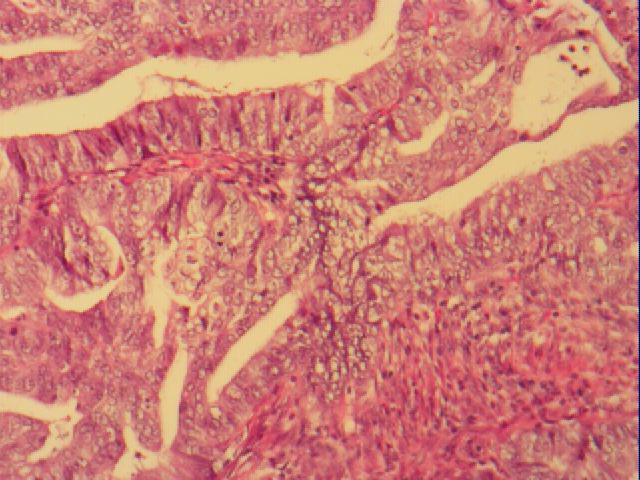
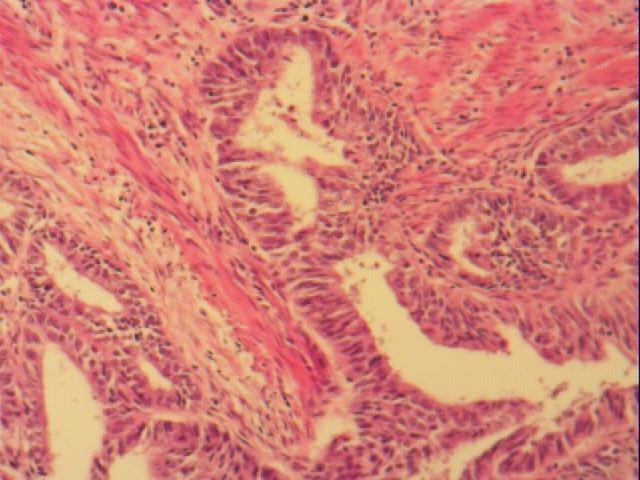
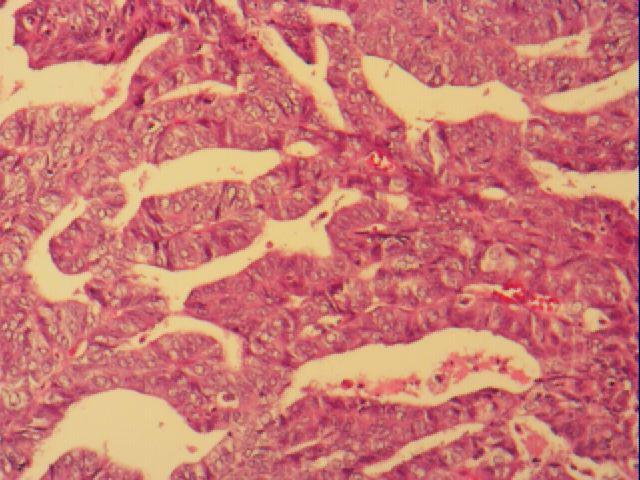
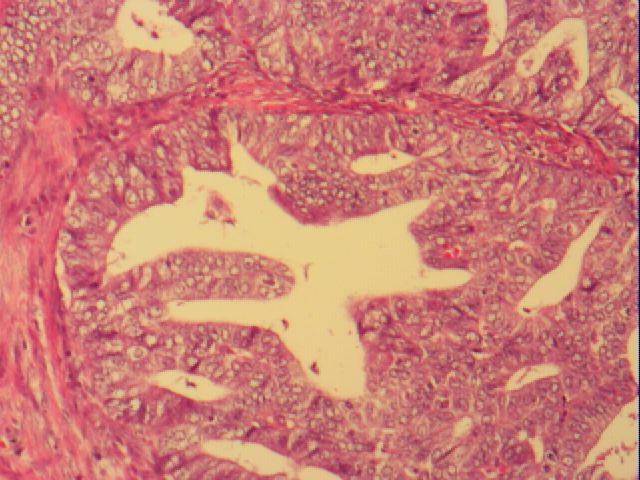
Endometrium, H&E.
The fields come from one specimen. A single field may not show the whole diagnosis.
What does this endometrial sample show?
Endometrial adenocarcinoma.